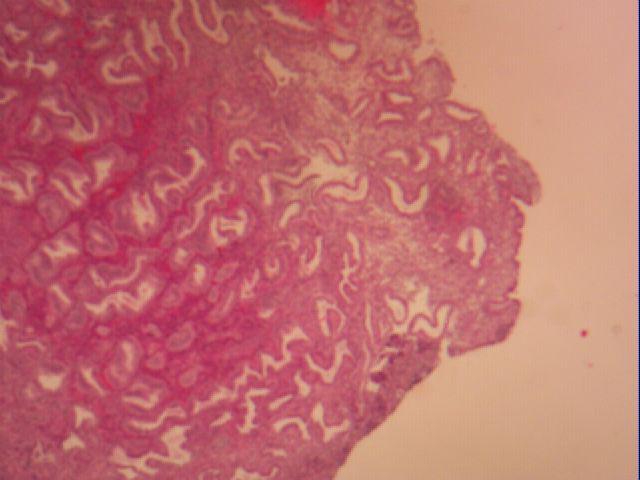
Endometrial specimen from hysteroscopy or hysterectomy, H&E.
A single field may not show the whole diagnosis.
Impression: normal secretory endometrium.